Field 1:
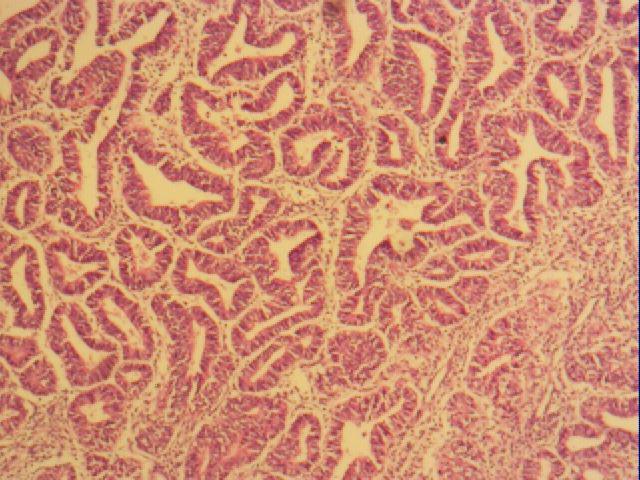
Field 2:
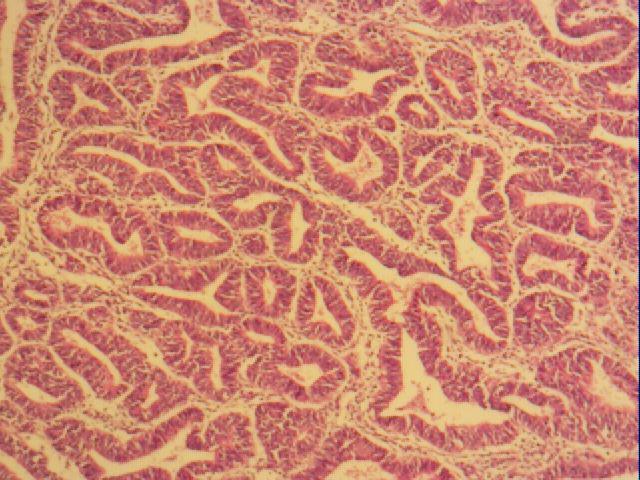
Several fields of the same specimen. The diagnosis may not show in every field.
Endometrial tissue, hematoxylin and eosin.
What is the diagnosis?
Endometrial hyperplasia, complex pattern.